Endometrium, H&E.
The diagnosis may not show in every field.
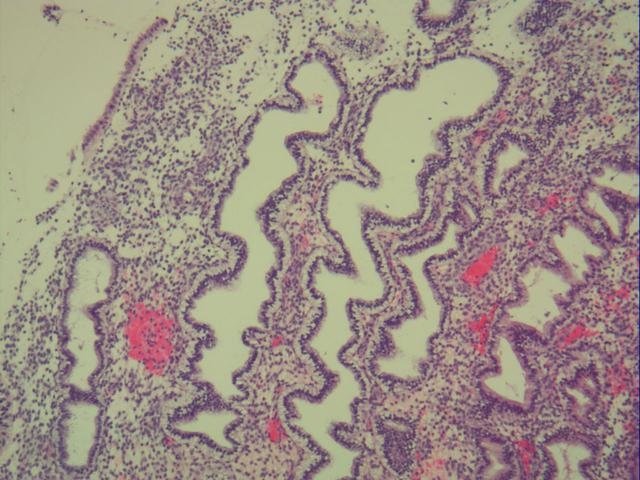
Diagnosis: secretory-phase endometrium.